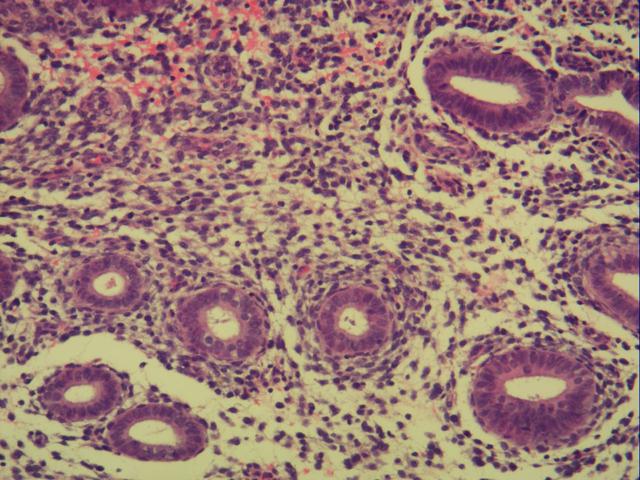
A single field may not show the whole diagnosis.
Endometrium, H&E.
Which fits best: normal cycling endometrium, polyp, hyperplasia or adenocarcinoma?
Normal cycling endometrium.
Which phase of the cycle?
Proliferative.